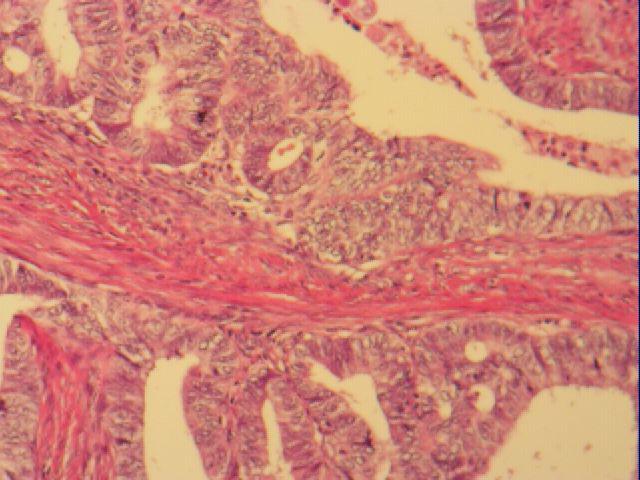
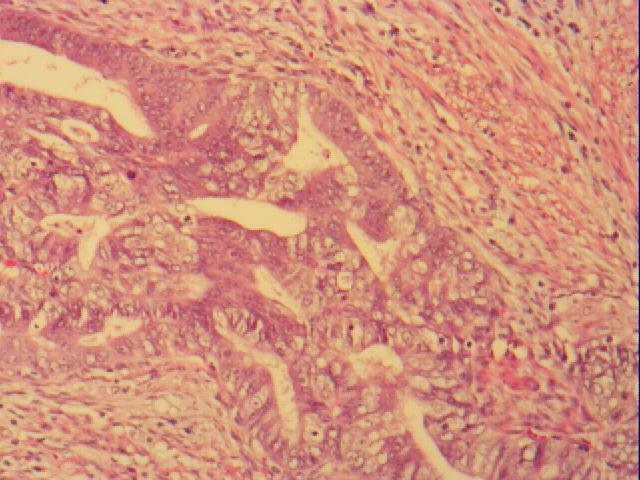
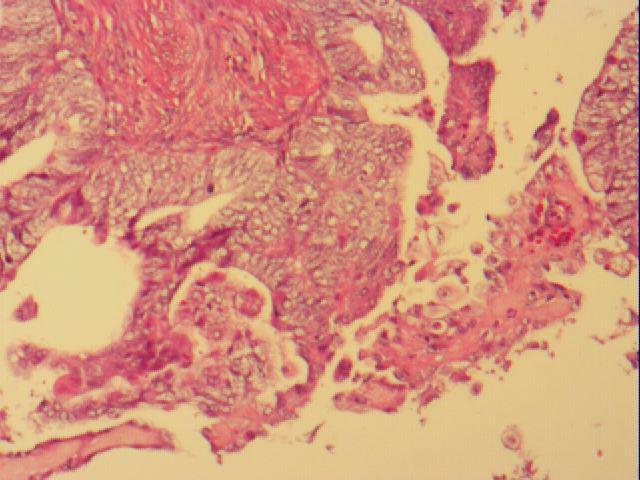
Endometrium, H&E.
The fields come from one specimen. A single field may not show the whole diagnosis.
The tissue shows endometrial adenocarcinoma.